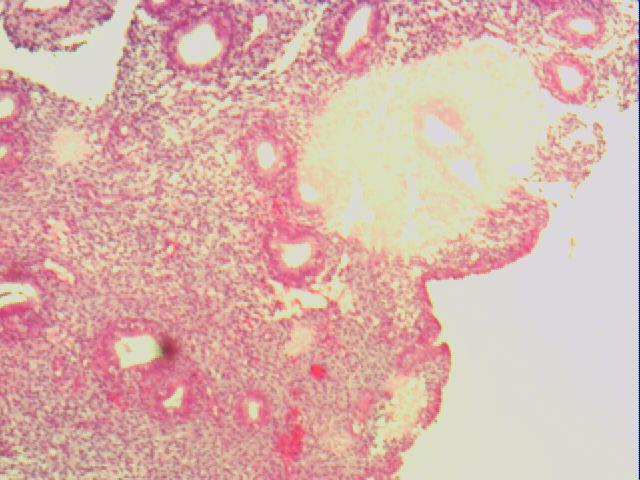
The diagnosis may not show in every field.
Endometrium, H&E.
The tissue shows proliferative-phase endometrium.